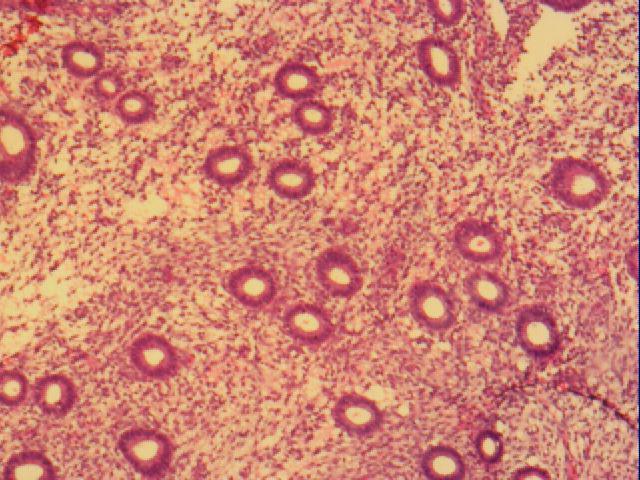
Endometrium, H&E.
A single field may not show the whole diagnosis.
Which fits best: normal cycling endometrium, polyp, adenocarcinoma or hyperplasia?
Normal cycling endometrium.
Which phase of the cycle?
Proliferative.